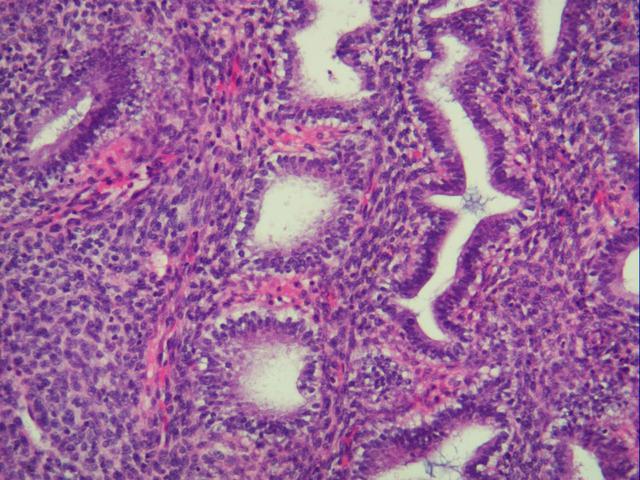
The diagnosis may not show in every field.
H&E section of the uterine lining.
Impression: secretory-phase endometrium.